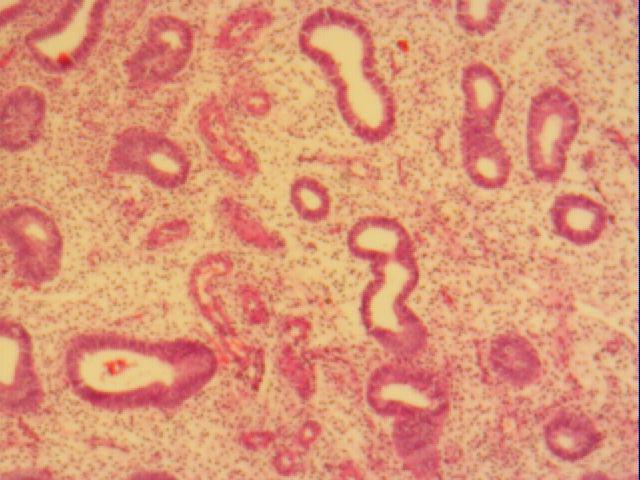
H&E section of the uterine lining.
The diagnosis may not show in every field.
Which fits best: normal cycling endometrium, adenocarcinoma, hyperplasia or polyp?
Polyp.